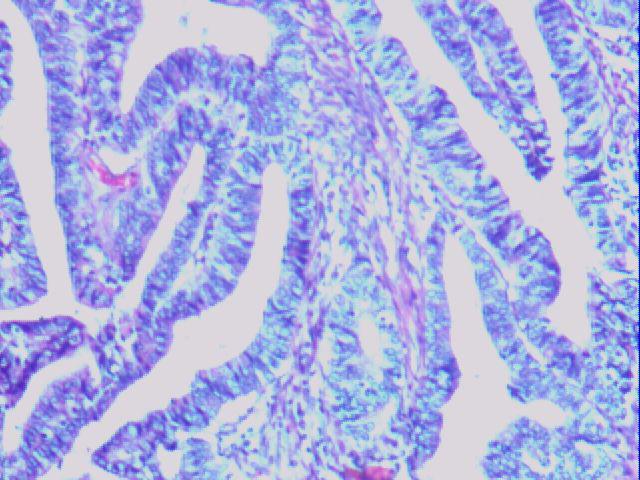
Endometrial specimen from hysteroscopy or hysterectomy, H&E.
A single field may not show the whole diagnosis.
Appearances are of adenocarcinoma of the endometrium.